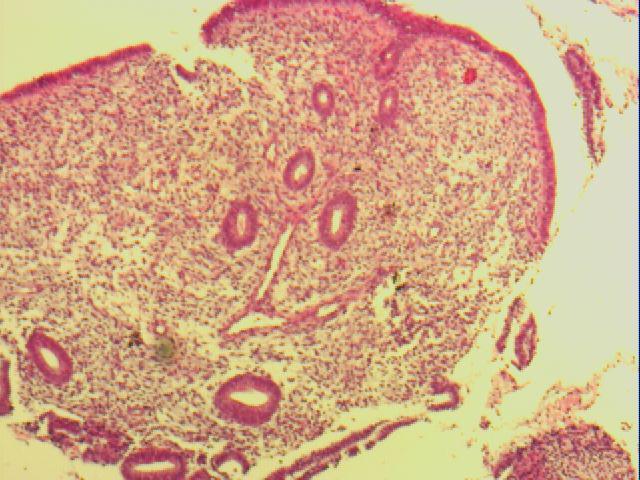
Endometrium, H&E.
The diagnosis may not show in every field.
Impression: normal endometrium, proliferative (follicular) phase.